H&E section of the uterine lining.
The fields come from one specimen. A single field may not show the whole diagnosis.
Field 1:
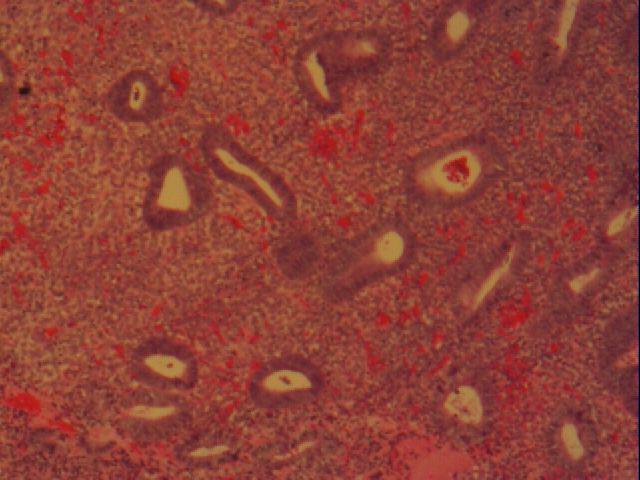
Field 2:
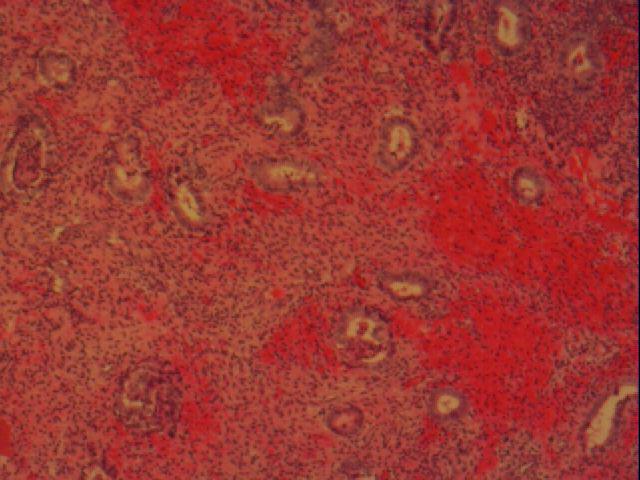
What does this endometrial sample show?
Endometrial polyp.